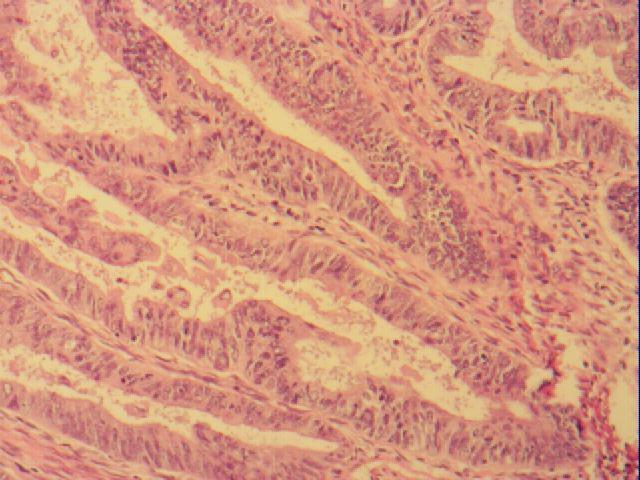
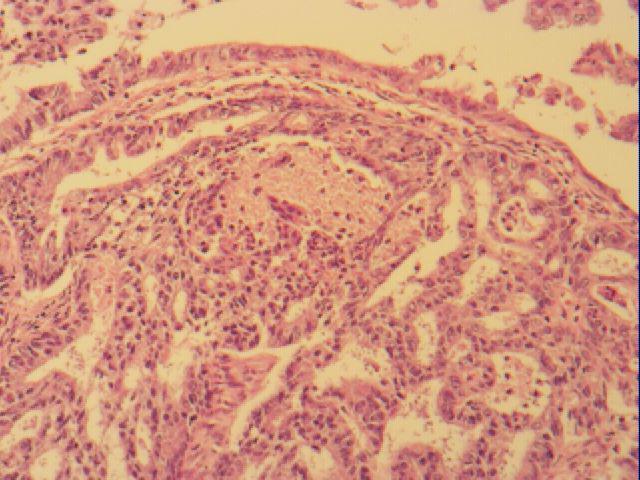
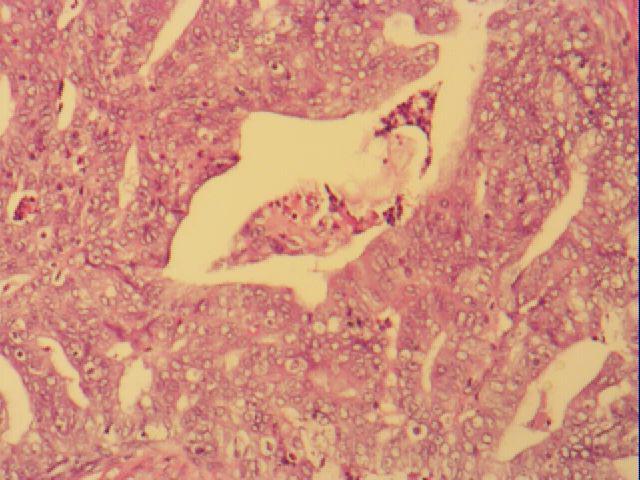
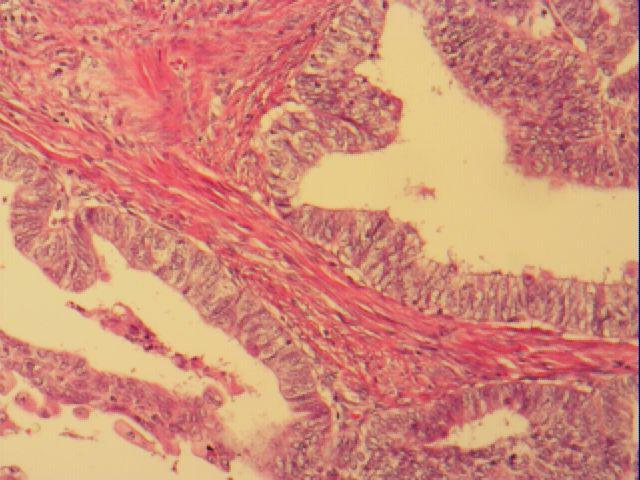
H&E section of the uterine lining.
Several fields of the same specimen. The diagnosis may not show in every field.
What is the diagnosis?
Adenocarcinoma of the endometrium.